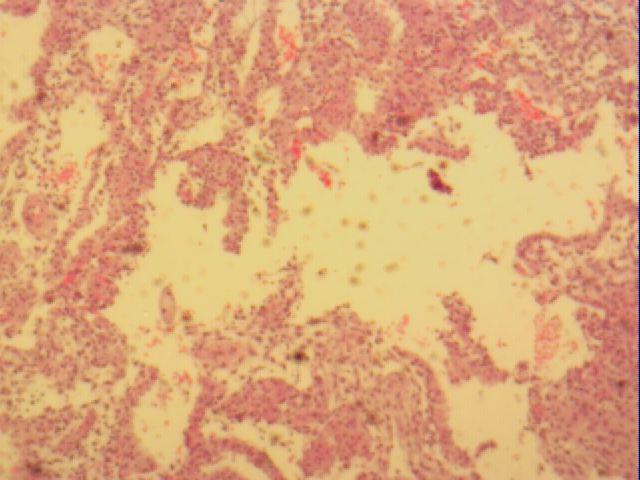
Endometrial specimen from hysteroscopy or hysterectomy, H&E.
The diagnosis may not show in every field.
The tissue shows normal secretory endometrium.